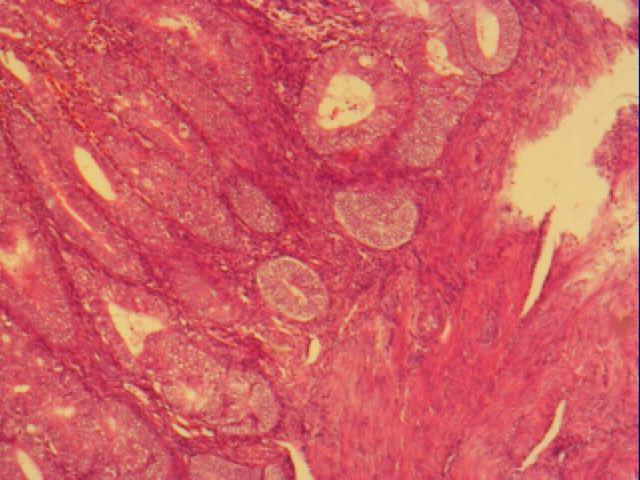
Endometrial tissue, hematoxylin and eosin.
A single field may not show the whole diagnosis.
Appearances are of endometrial adenocarcinoma.